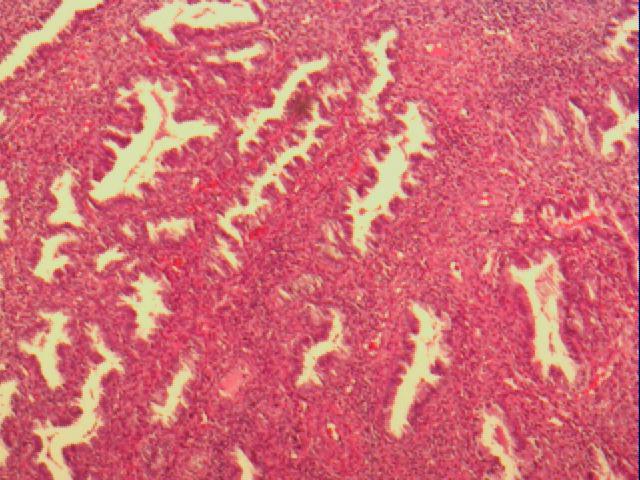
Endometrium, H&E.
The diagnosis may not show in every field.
Appearances are of normal secretory endometrium.